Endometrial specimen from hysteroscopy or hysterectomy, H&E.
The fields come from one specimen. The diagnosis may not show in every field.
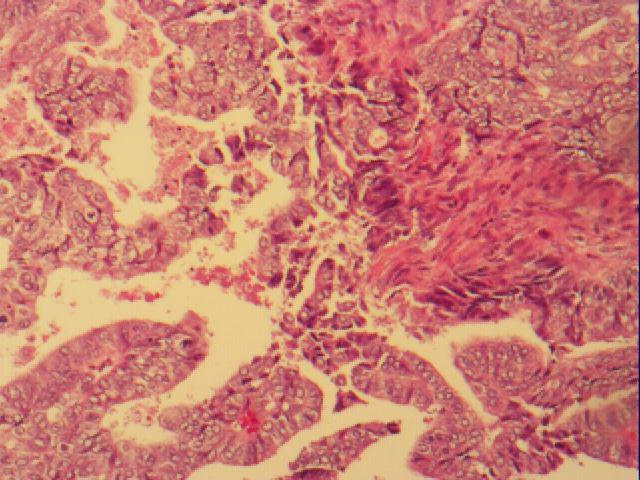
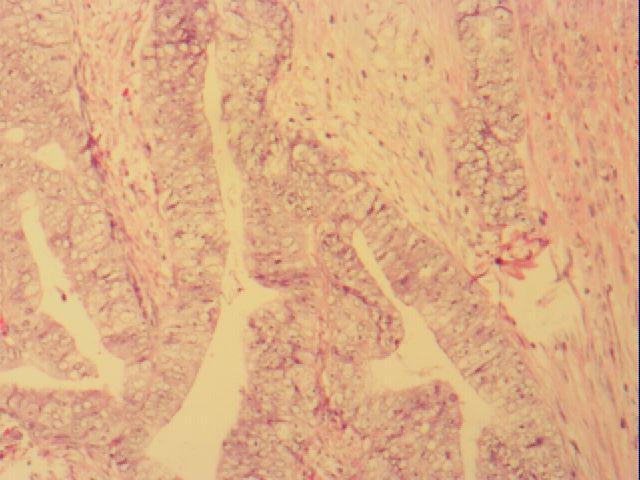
Diagnosis: endometrial adenocarcinoma.